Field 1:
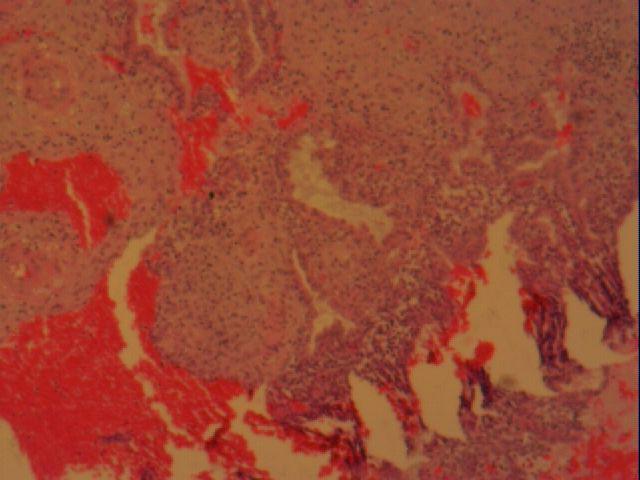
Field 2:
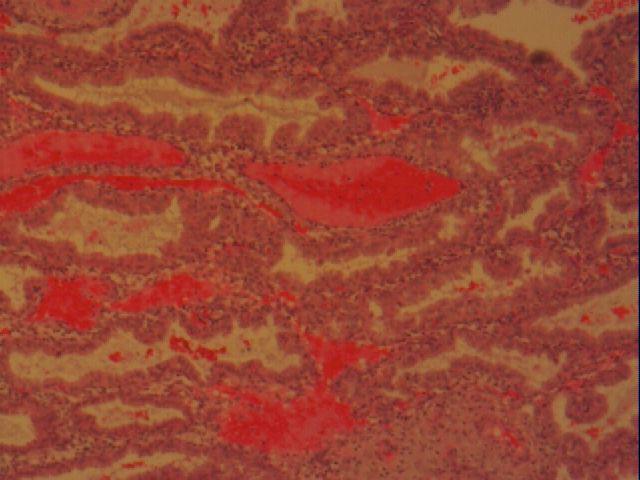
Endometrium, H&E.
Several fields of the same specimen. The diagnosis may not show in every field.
The findings are those of secretory-phase endometrium.